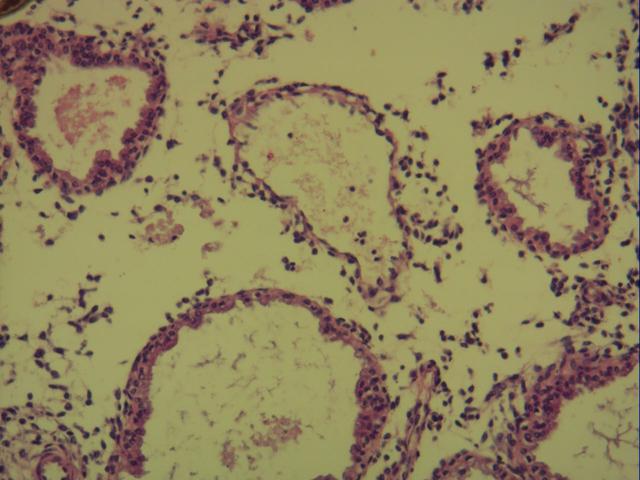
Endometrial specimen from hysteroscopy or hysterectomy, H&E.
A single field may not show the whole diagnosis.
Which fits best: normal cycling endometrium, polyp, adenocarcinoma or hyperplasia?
Normal cycling endometrium.
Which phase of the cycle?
Secretory.